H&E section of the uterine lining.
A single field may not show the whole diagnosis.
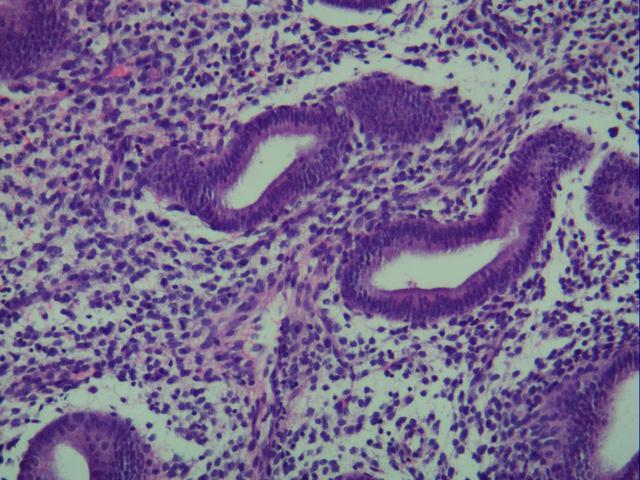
Appearances are of normal proliferative endometrium.